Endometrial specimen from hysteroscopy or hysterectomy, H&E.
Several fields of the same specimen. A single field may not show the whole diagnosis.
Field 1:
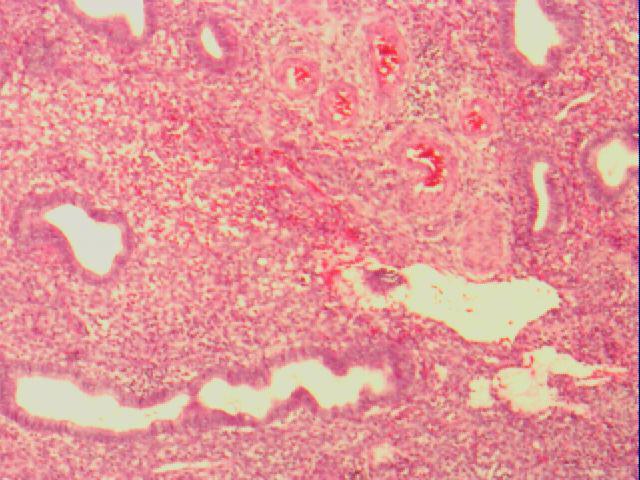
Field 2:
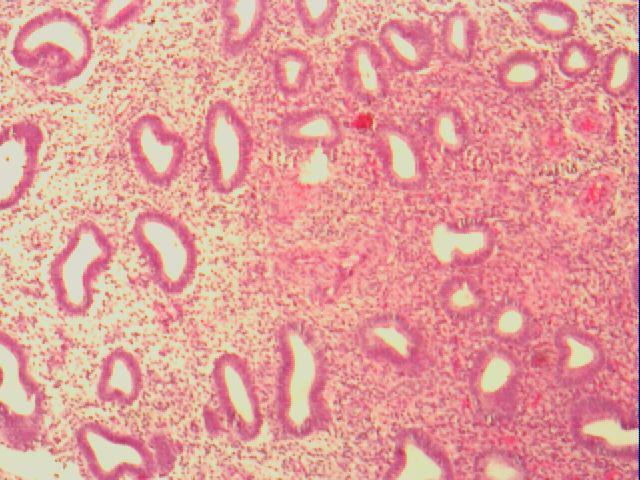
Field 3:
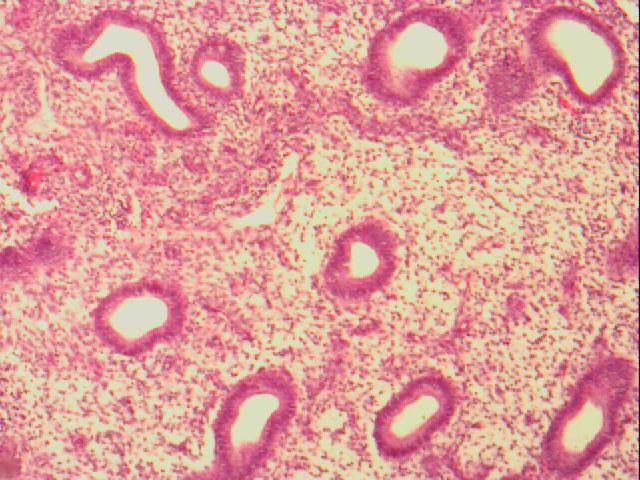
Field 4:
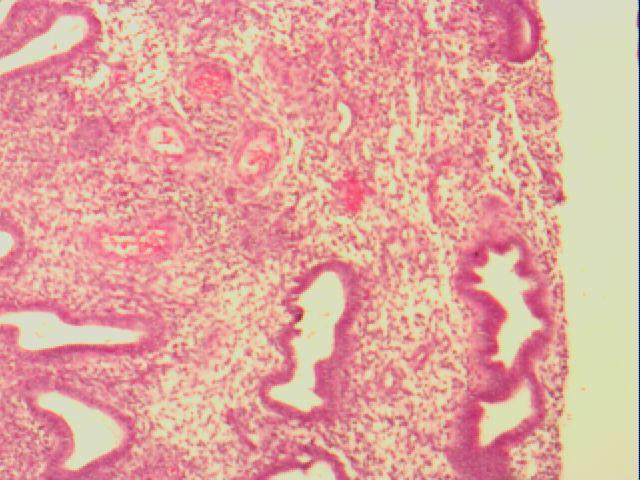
Appearances are of a benign endometrial polyp.